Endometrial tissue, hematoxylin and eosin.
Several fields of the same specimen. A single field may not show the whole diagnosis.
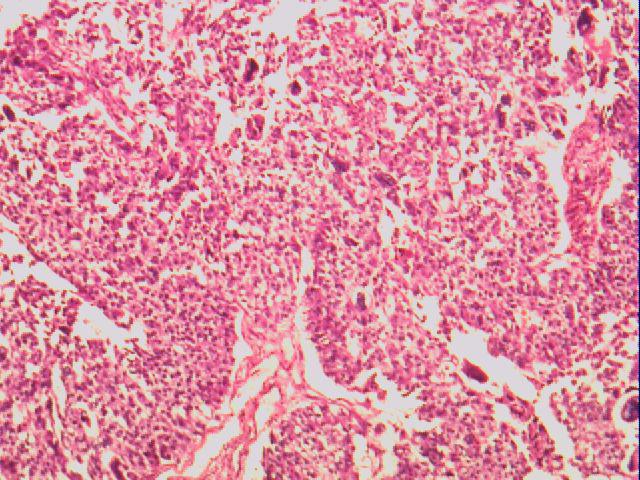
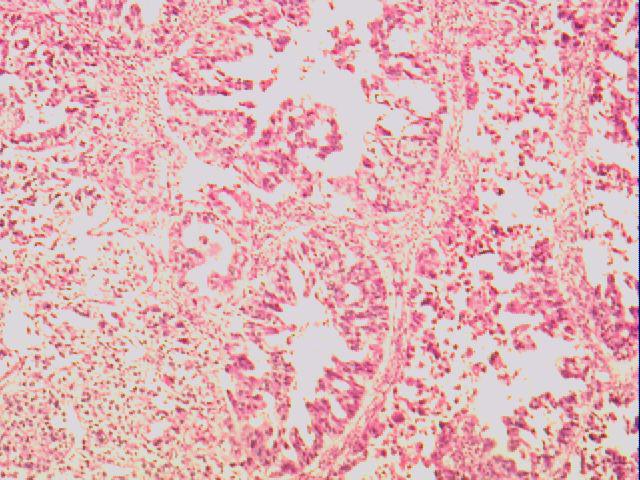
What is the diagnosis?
Adenocarcinoma of the endometrium.